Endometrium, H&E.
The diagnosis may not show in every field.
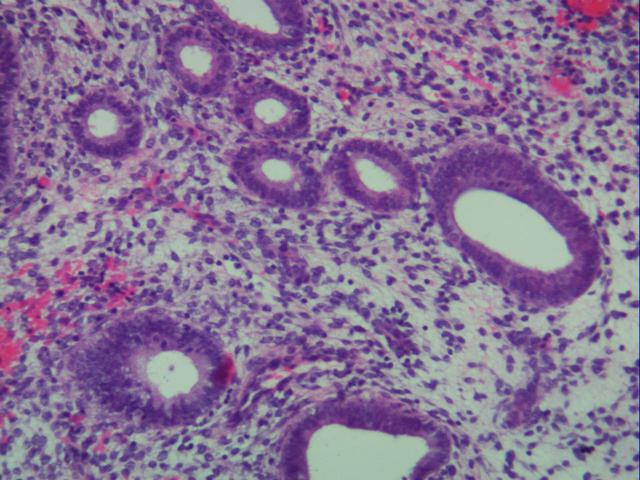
Impression: normal proliferative endometrium.